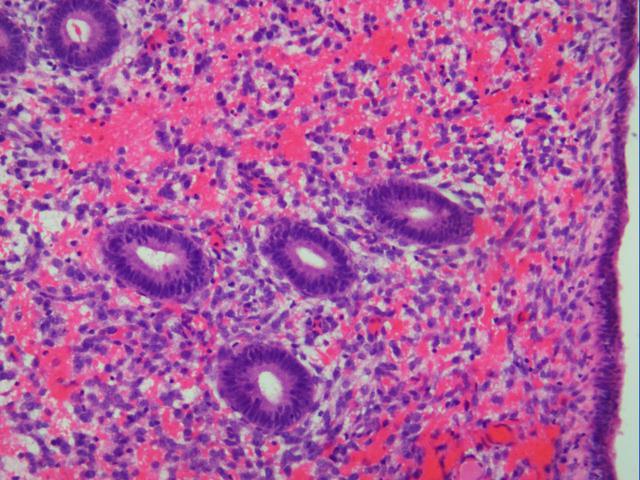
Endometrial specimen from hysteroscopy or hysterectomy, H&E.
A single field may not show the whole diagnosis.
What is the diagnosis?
Proliferative-phase endometrium.